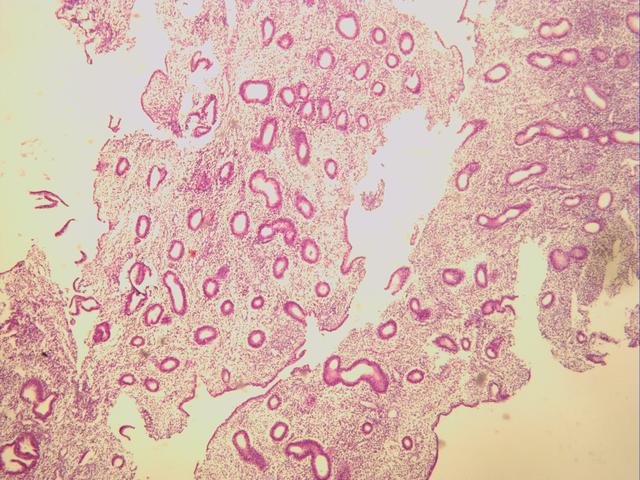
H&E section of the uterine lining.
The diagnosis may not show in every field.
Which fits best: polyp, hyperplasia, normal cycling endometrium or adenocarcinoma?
Normal cycling endometrium.
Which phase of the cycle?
Proliferative.